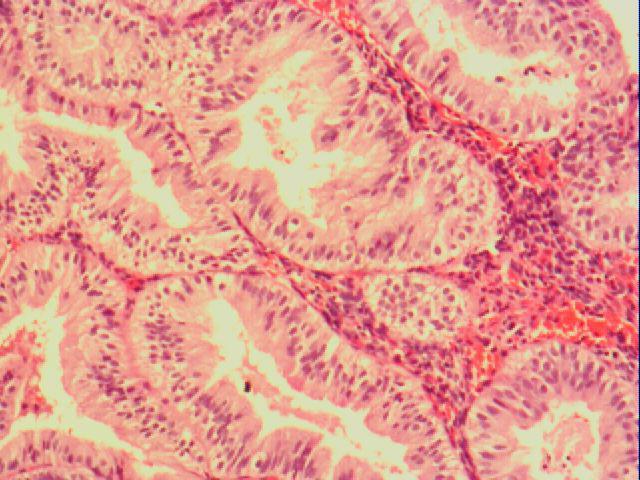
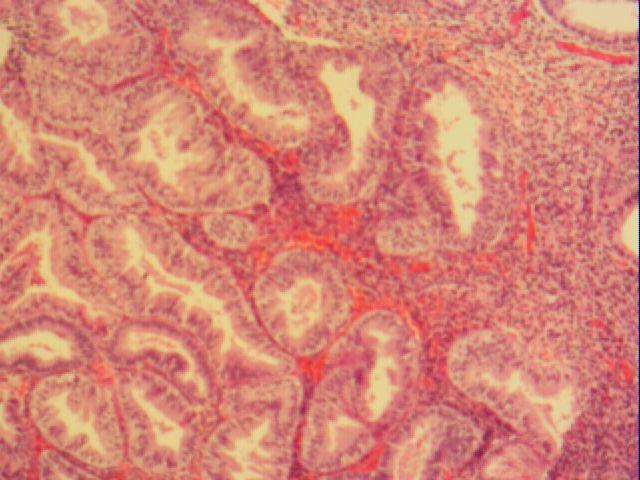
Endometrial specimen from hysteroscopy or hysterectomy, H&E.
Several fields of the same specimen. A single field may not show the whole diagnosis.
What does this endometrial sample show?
Complex endometrial hyperplasia.